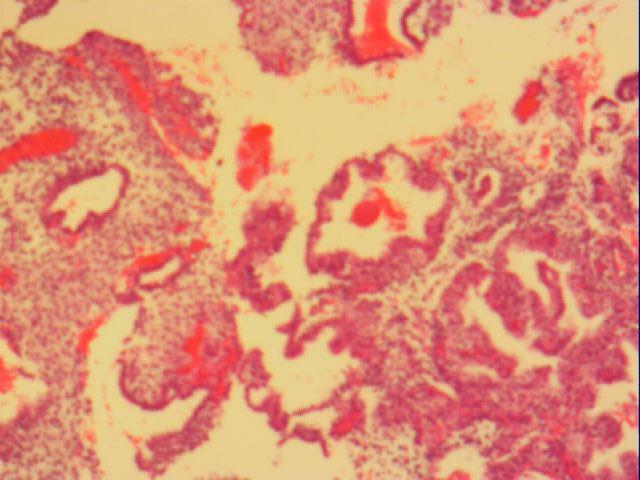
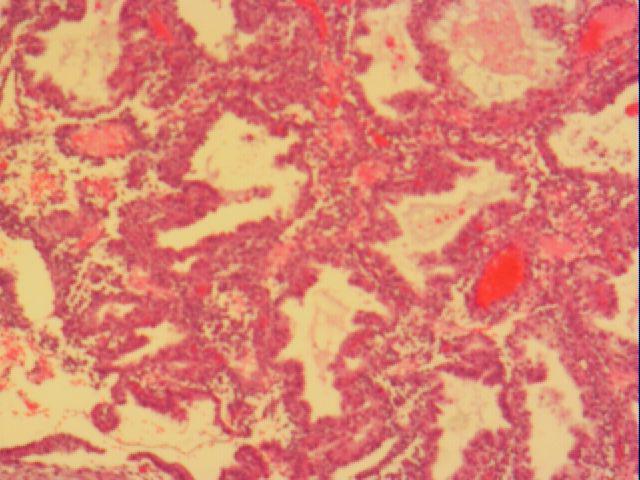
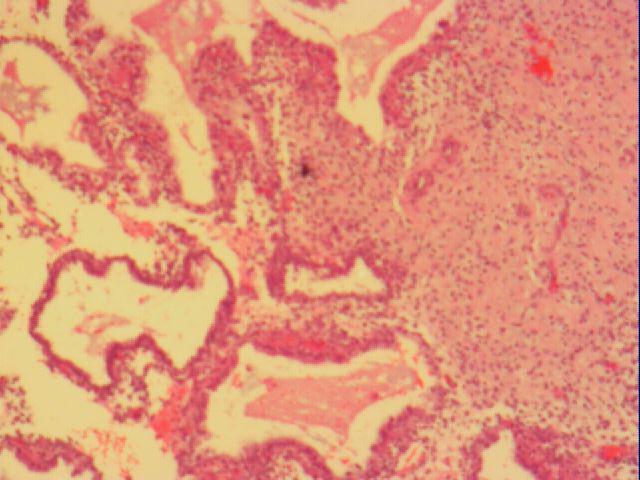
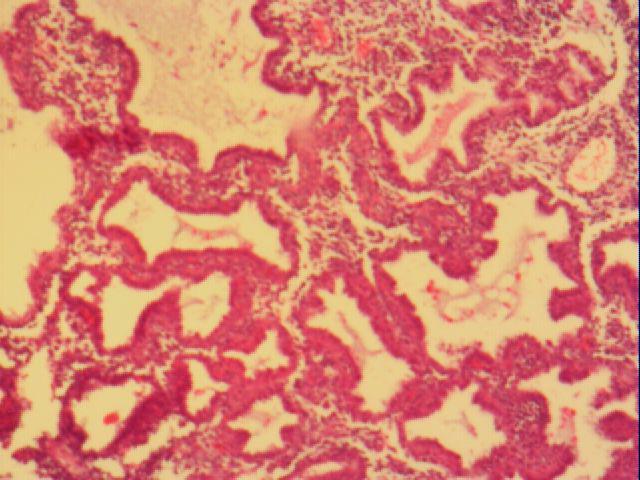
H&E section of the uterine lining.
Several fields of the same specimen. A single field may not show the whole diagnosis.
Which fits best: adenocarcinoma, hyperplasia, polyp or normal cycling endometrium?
Normal cycling endometrium.
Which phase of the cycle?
Secretory.